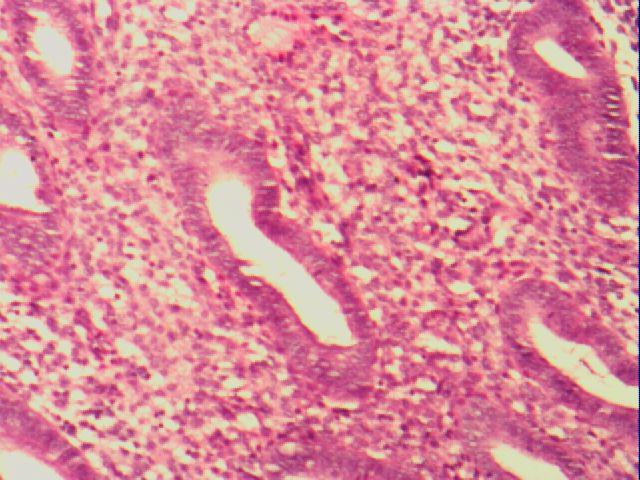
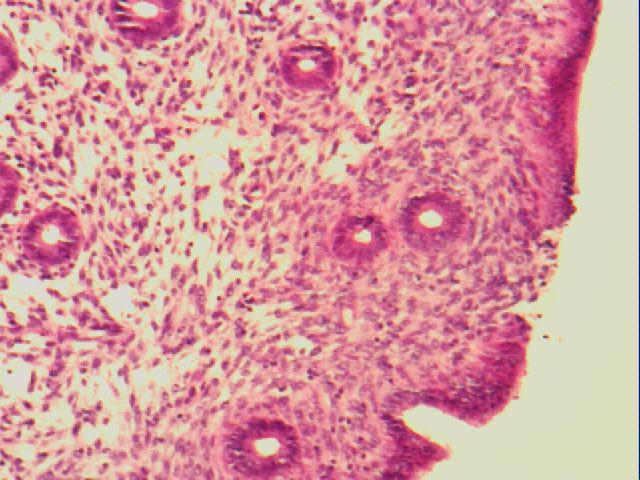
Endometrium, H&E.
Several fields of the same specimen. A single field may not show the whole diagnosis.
Diagnosis: proliferative-phase endometrium.